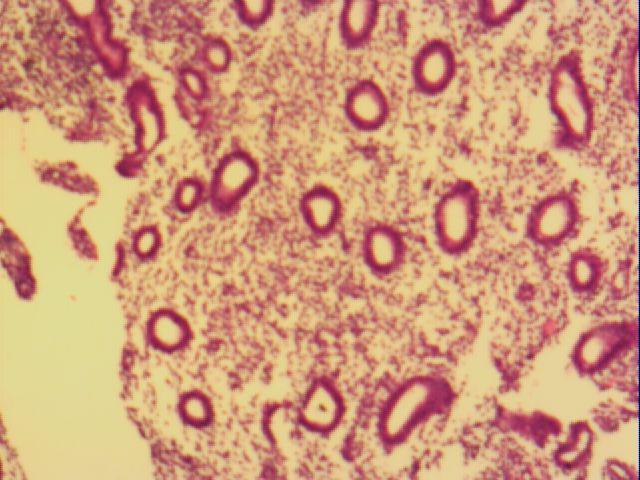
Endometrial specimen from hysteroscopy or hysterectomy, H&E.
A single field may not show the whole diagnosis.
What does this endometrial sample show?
Normal endometrium, proliferative (follicular) phase.